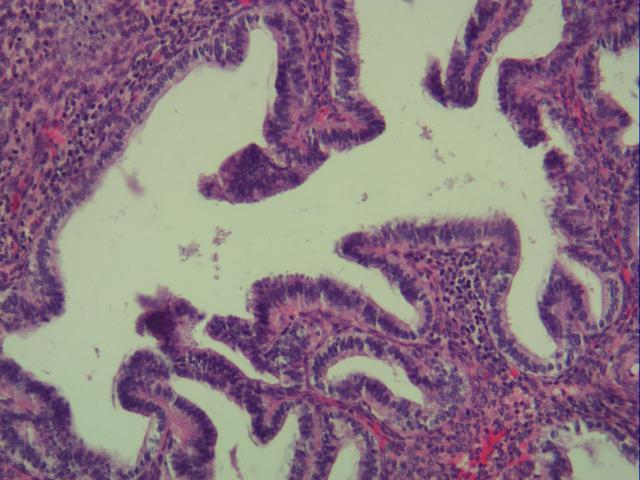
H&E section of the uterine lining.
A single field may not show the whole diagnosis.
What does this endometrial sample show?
Secretory-phase endometrium.